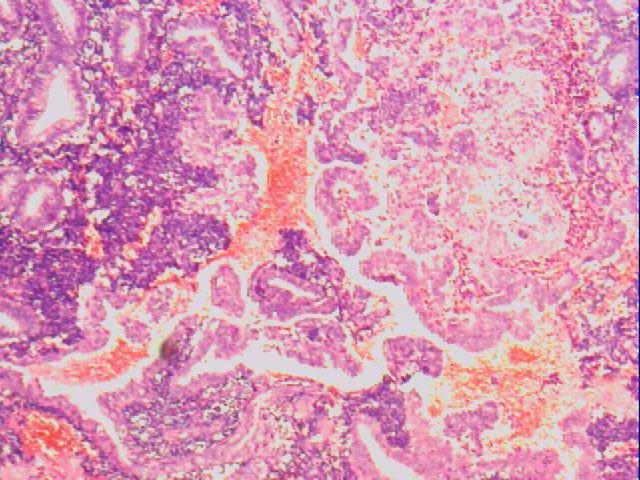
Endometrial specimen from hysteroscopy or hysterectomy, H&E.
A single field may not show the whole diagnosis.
Appearances are of complex endometrial hyperplasia.